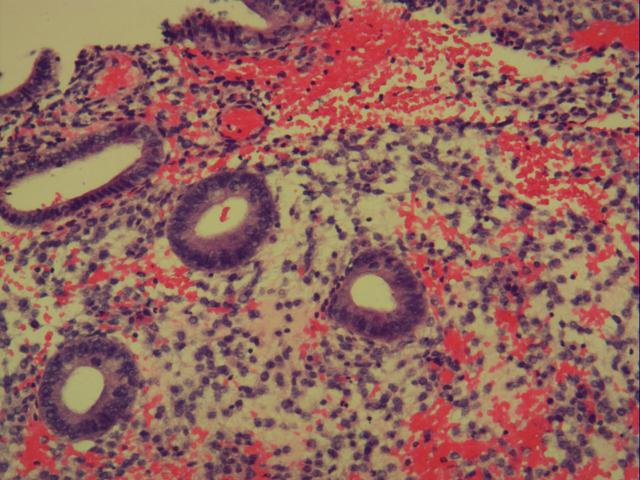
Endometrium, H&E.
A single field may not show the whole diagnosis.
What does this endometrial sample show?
Proliferative-phase endometrium.